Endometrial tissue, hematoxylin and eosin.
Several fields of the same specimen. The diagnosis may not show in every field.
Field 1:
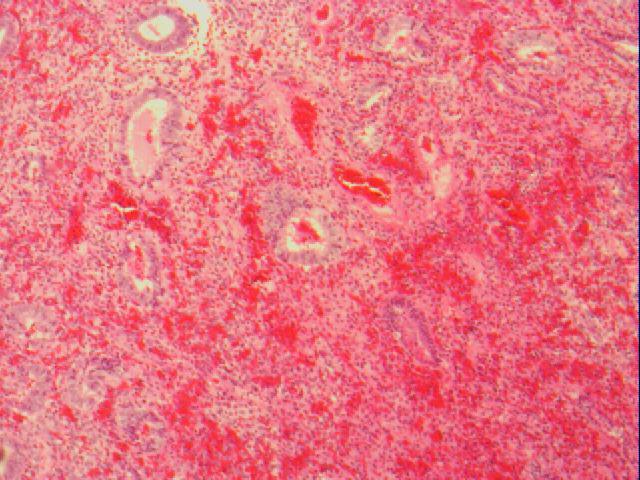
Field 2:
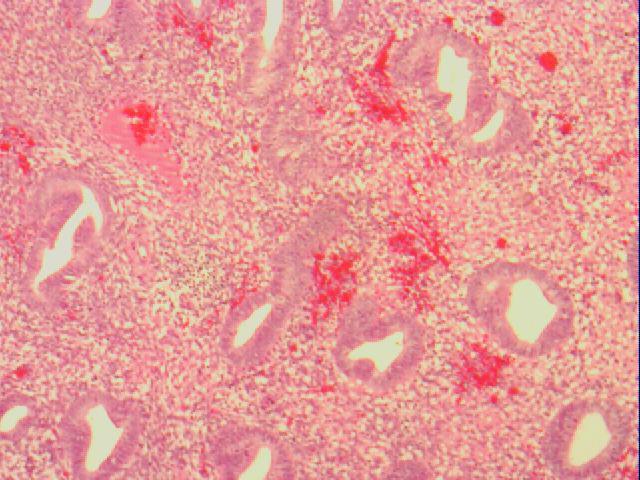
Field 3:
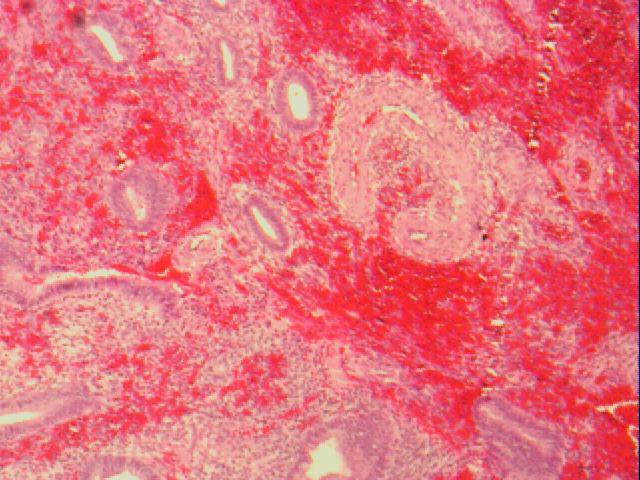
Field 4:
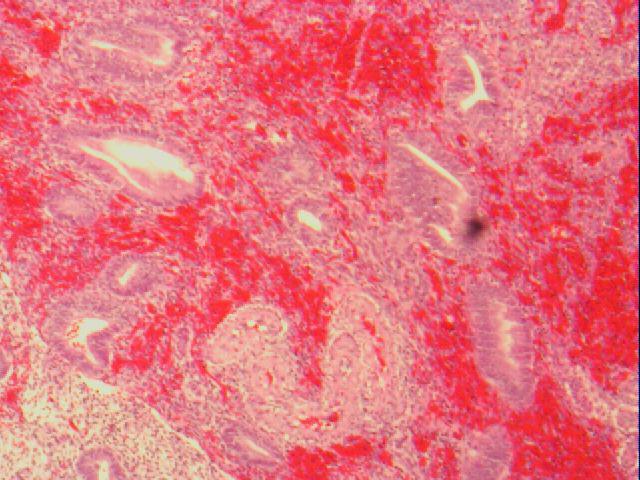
Appearances are of an endometrial polyp.